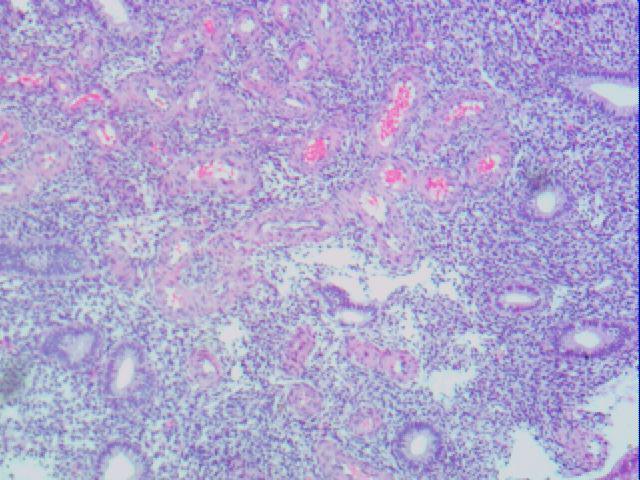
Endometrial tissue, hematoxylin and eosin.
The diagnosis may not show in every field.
Impression: benign endometrial polyp.